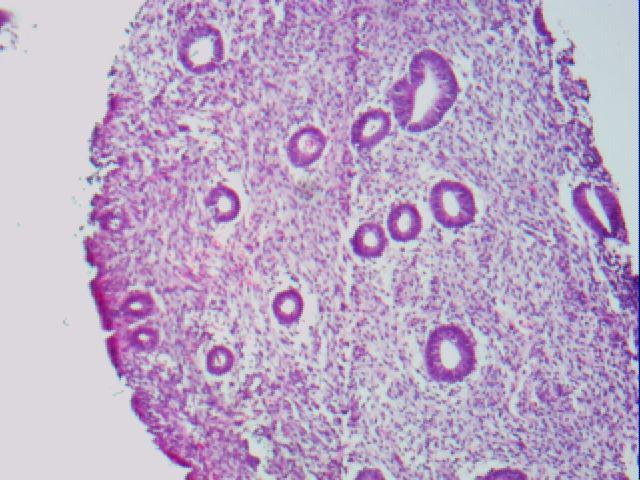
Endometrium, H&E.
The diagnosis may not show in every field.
Impression: normal proliferative endometrium.